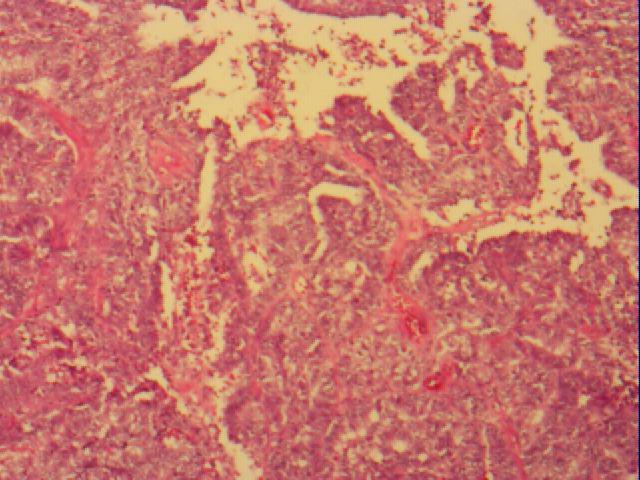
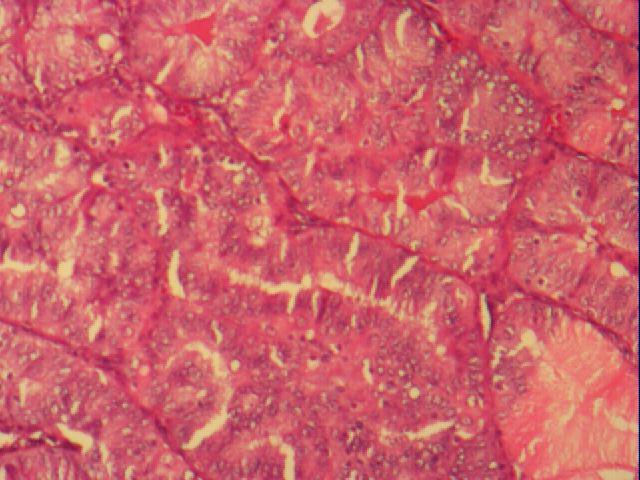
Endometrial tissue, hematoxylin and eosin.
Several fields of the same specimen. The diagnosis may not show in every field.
Diagnosis: adenocarcinoma of the endometrium.